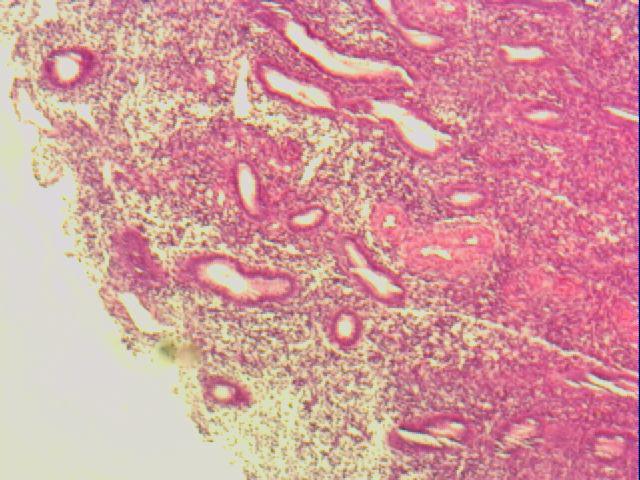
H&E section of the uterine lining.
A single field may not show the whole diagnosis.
The findings are those of normal endometrium, proliferative (follicular) phase.